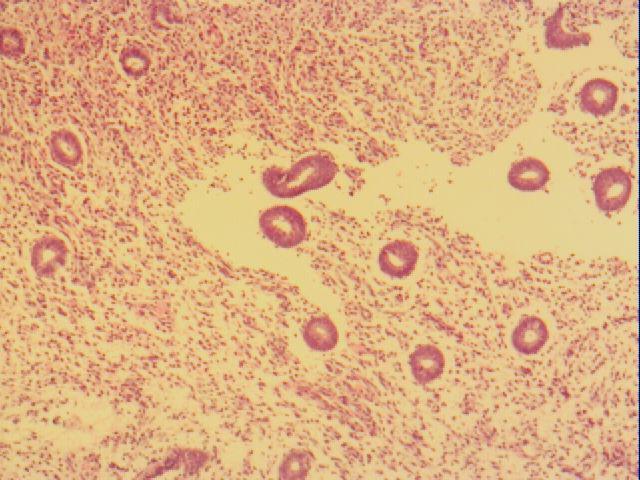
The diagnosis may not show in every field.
Endometrial tissue, hematoxylin and eosin.
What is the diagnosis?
Proliferative-phase endometrium.